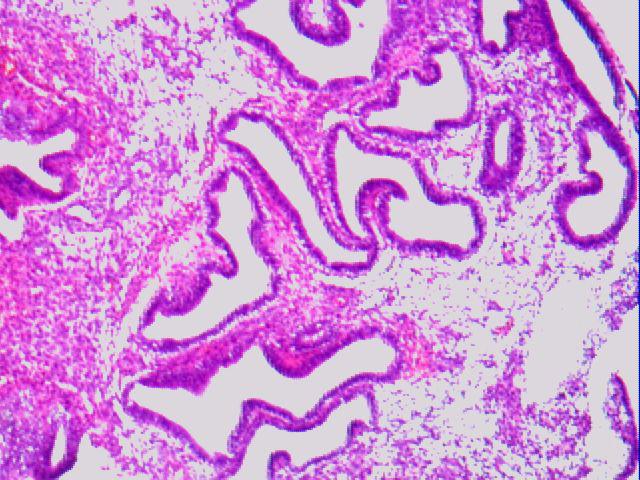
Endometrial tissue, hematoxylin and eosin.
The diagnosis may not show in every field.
Appearances are of normal endometrium, secretory (luteal) phase.